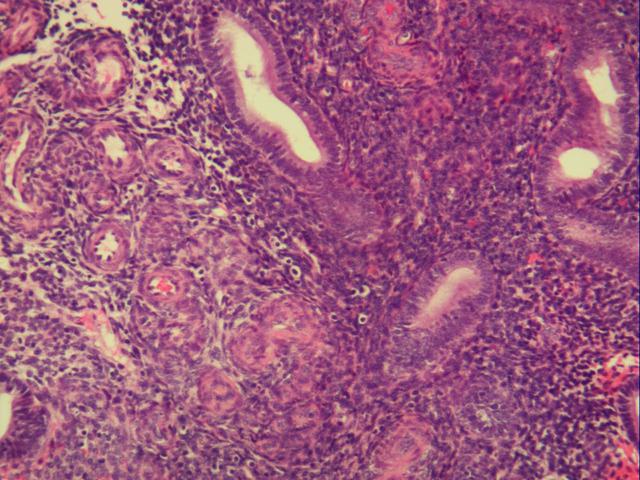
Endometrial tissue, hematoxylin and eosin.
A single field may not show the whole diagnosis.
Appearances are of an endometrial polyp.